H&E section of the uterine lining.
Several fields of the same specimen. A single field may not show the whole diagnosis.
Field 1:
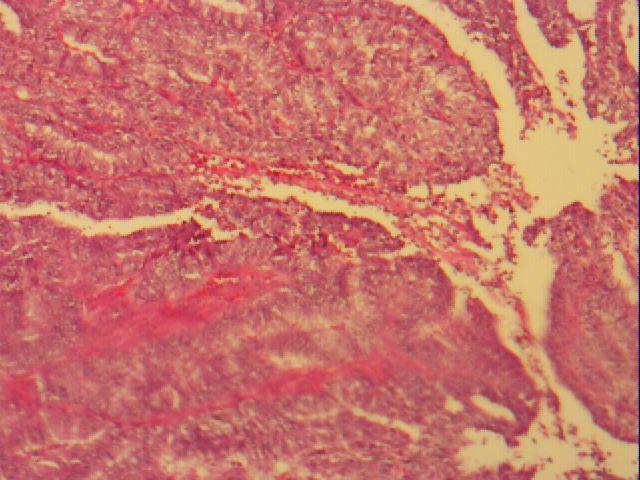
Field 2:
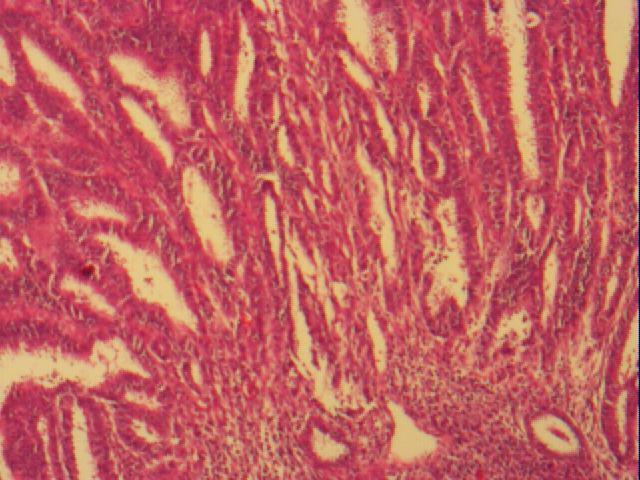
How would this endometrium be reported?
Adenocarcinoma of the endometrium.